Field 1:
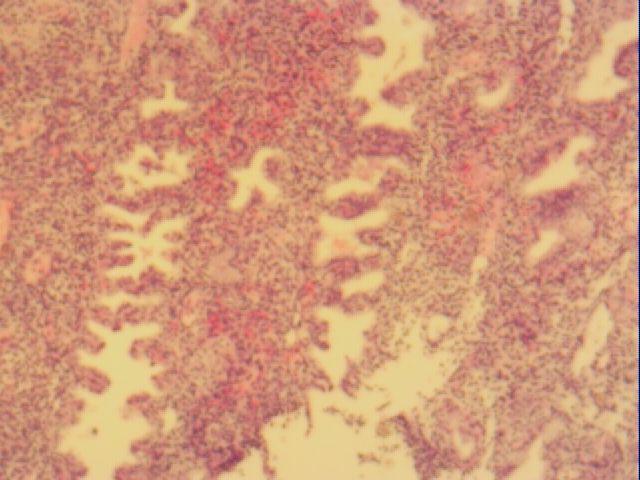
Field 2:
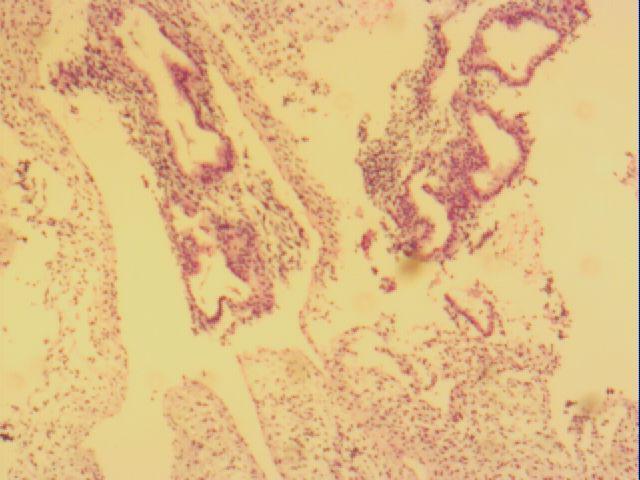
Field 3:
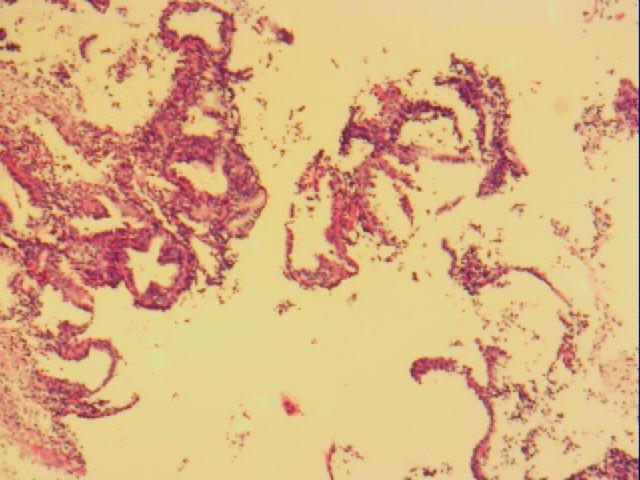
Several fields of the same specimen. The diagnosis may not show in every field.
Endometrial specimen from hysteroscopy or hysterectomy, H&E.
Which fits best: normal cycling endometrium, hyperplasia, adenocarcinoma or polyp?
Normal cycling endometrium.
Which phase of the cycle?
Secretory.